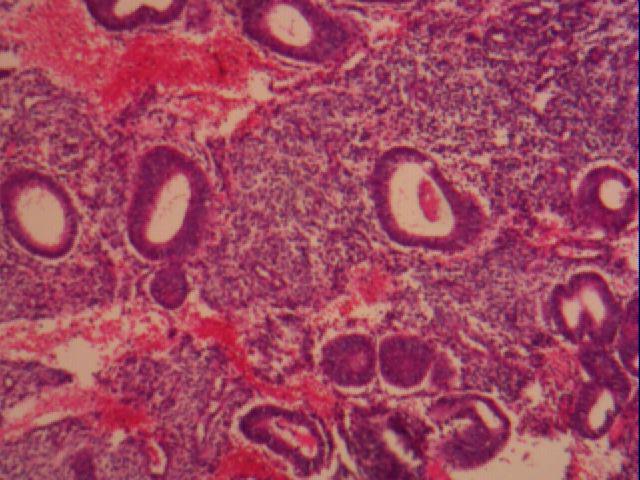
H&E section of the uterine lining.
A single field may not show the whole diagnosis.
Diagnosis: normal endometrium, proliferative (follicular) phase.